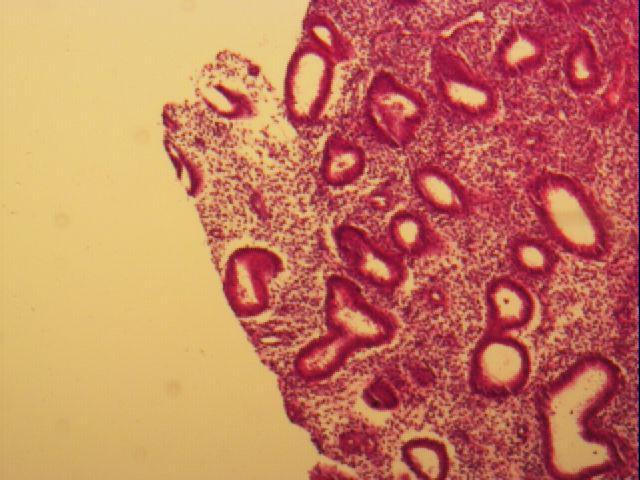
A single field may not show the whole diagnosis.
H&E section of the uterine lining.
Impression: normal proliferative endometrium.